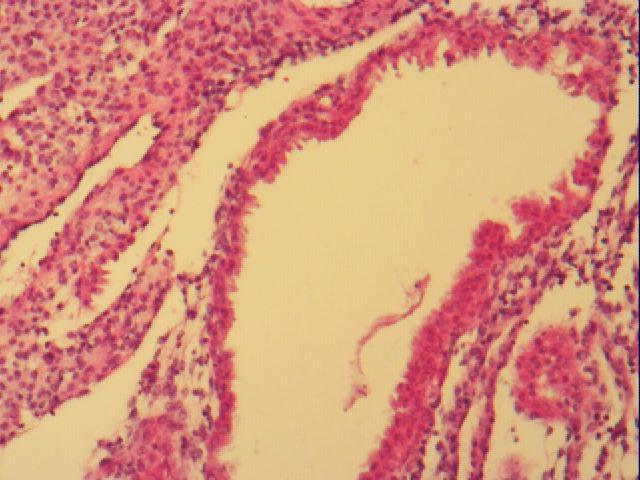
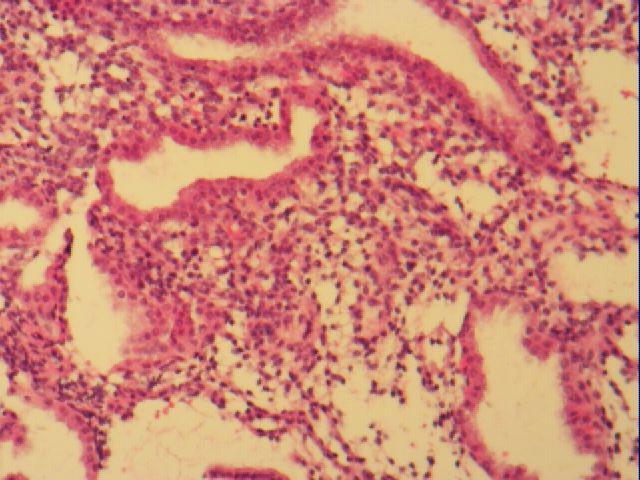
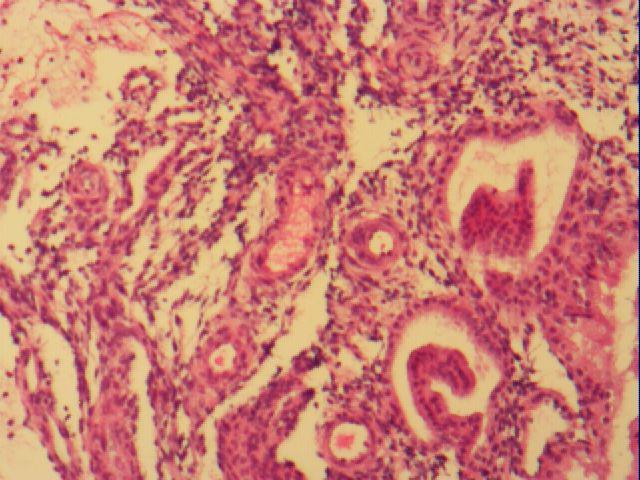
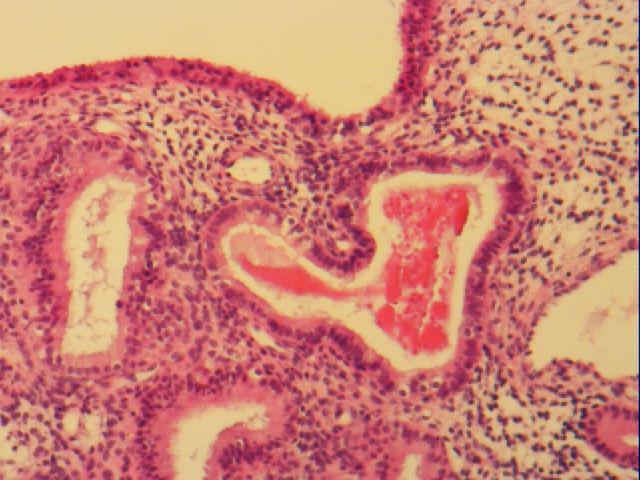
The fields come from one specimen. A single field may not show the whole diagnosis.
H&E section of the uterine lining.
Diagnosis: normal secretory endometrium.